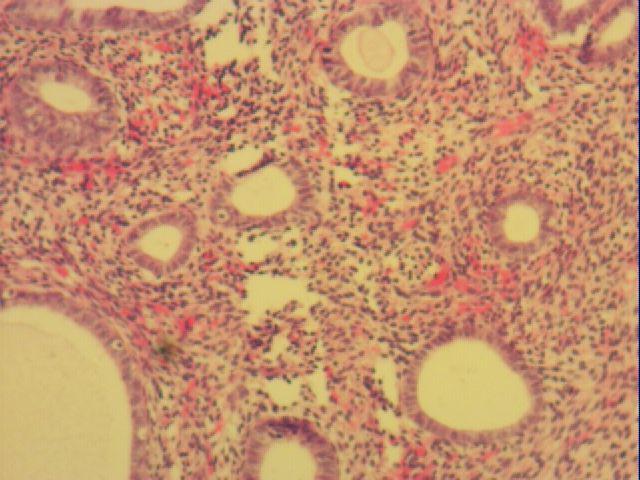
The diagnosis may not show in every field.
Endometrial specimen from hysteroscopy or hysterectomy, H&E.
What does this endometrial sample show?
Endometrial polyp.